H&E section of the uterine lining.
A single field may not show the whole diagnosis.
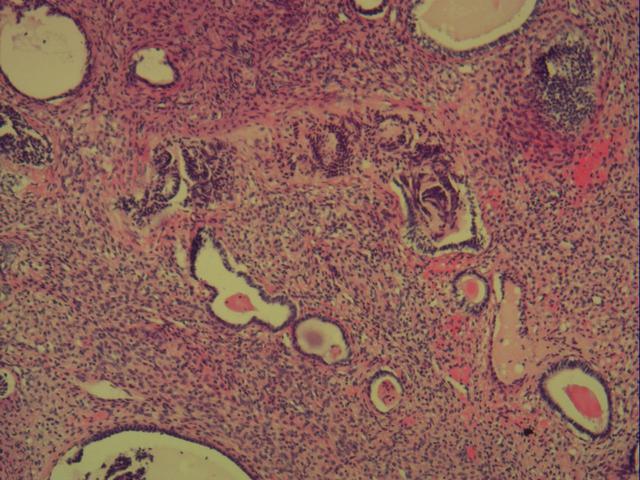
Impression: benign endometrial polyp.